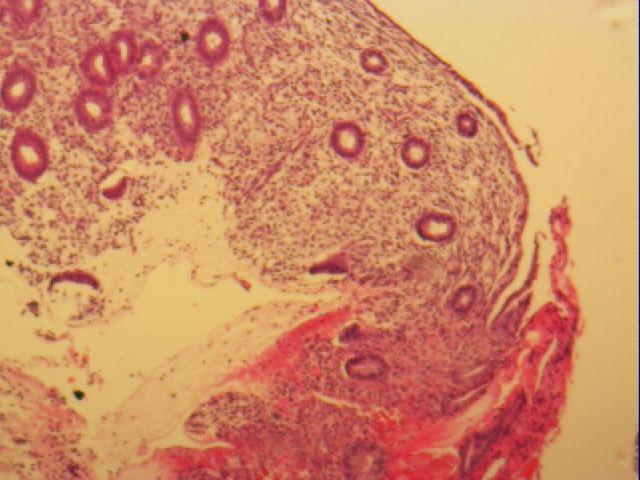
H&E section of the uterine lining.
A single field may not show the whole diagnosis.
Impression: proliferative-phase endometrium.